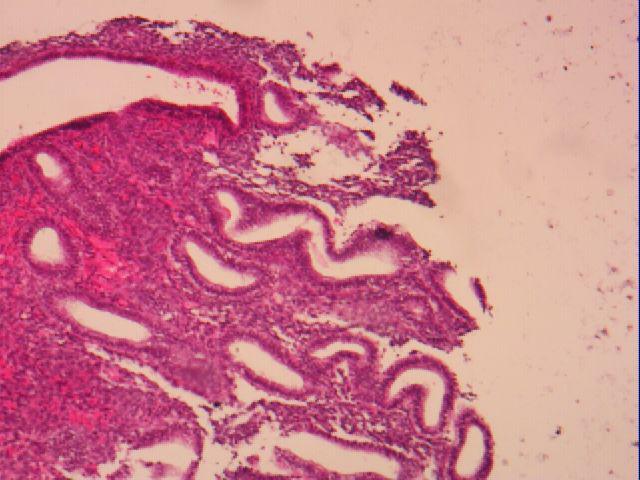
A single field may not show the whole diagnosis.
Endometrium, H&E.
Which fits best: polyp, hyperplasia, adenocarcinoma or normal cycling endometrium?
Polyp.